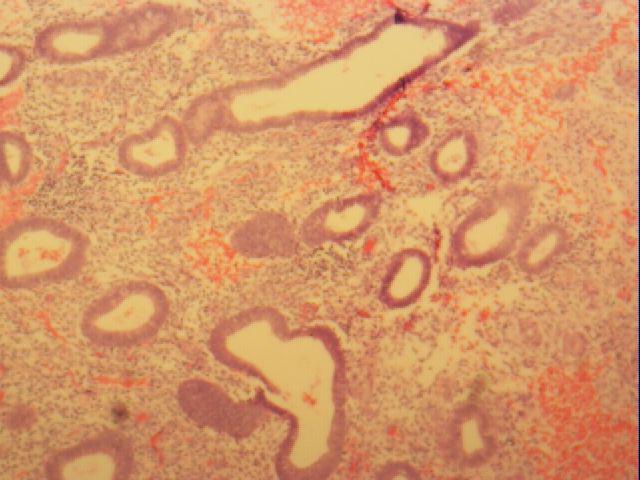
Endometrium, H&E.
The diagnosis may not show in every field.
The tissue shows proliferative-phase endometrium.